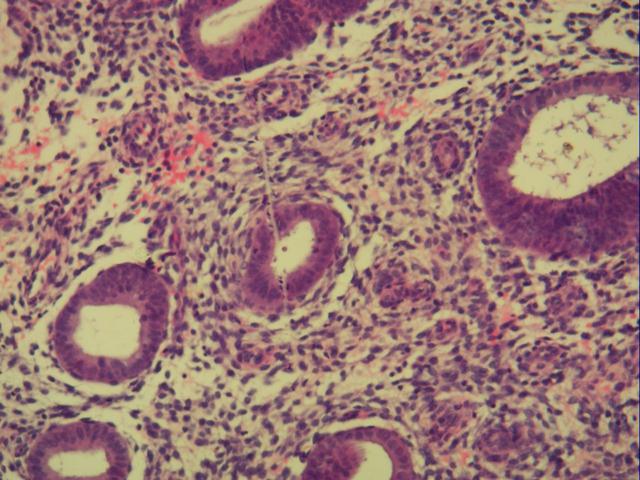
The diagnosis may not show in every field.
Endometrium, H&E.
Impression: proliferative-phase endometrium.